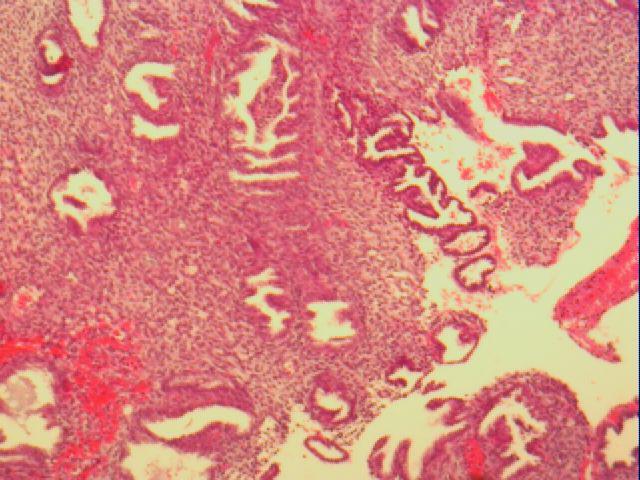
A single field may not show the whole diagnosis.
Endometrial specimen from hysteroscopy or hysterectomy, H&E.
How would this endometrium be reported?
Secretory-phase endometrium.